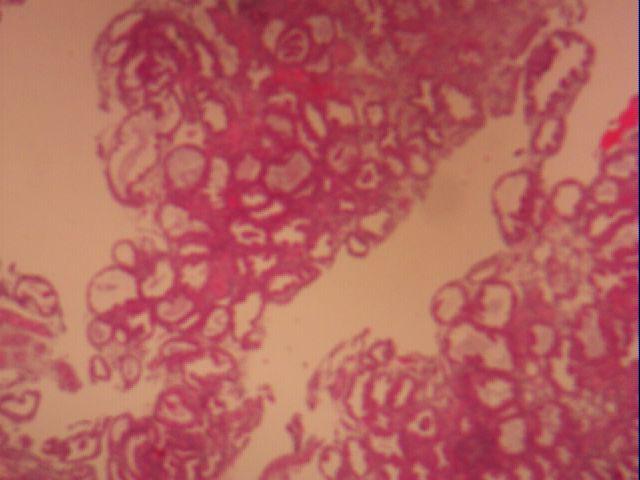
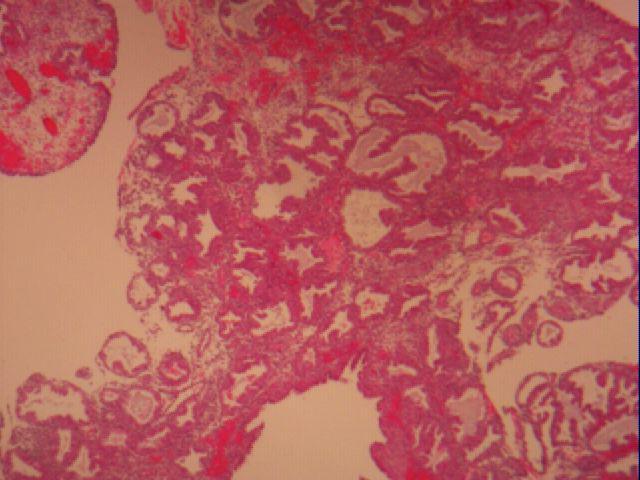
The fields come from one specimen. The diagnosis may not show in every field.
H&E section of the uterine lining.
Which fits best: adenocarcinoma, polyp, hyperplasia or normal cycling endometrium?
Normal cycling endometrium.
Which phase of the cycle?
Secretory.